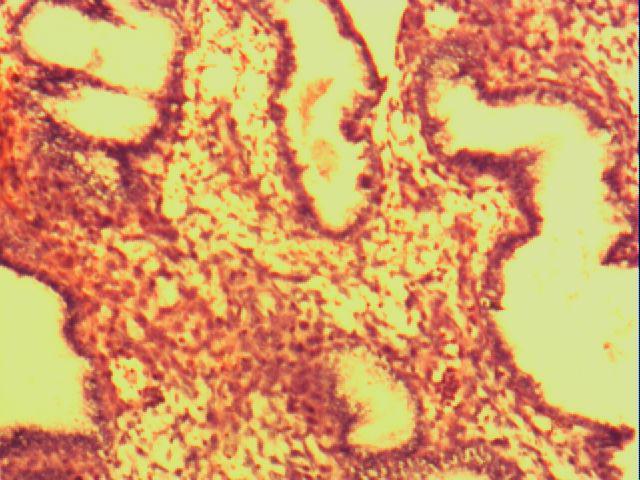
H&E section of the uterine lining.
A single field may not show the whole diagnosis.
Diagnosis: normal secretory endometrium.